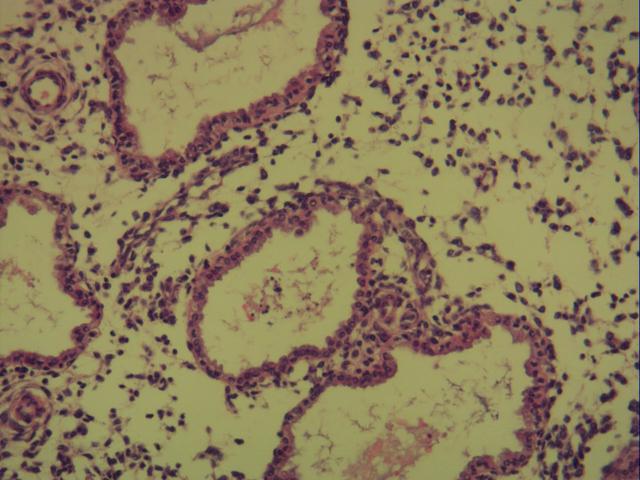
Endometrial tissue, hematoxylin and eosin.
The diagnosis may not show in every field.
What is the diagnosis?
Normal endometrium, secretory (luteal) phase.